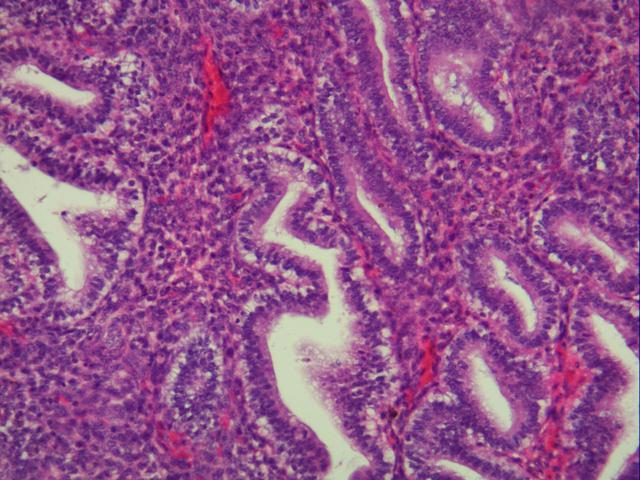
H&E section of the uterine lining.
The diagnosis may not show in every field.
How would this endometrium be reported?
Normal secretory endometrium.